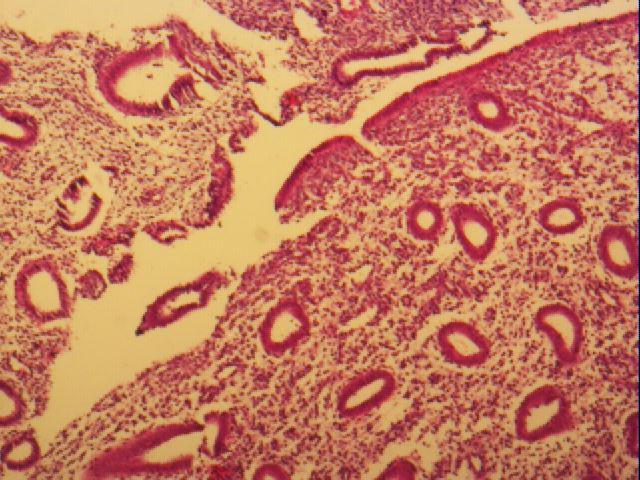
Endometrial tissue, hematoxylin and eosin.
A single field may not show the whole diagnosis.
The findings are those of normal proliferative endometrium.